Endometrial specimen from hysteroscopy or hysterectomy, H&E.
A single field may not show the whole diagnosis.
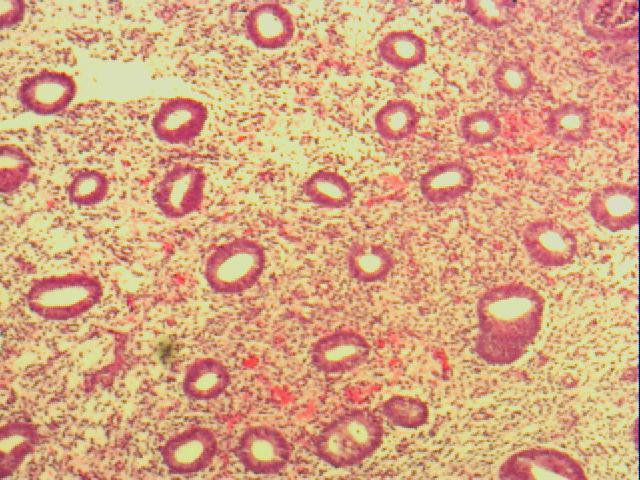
Diagnosis: endometrial polyp.